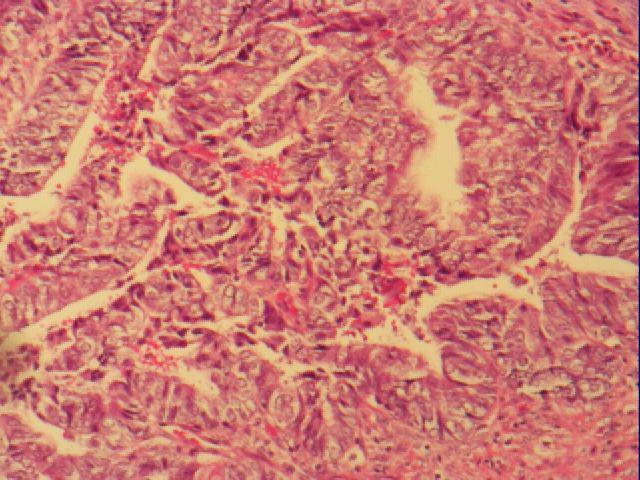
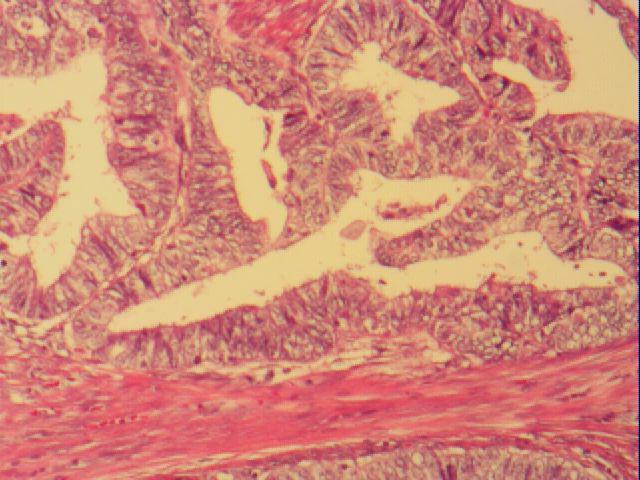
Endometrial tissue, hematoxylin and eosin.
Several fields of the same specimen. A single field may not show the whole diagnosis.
Impression: adenocarcinoma of the endometrium.